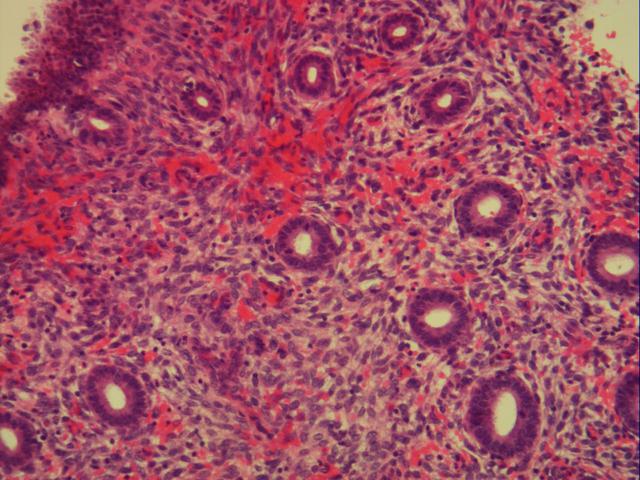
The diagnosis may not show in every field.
H&E section of the uterine lining.
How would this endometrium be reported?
Proliferative-phase endometrium.